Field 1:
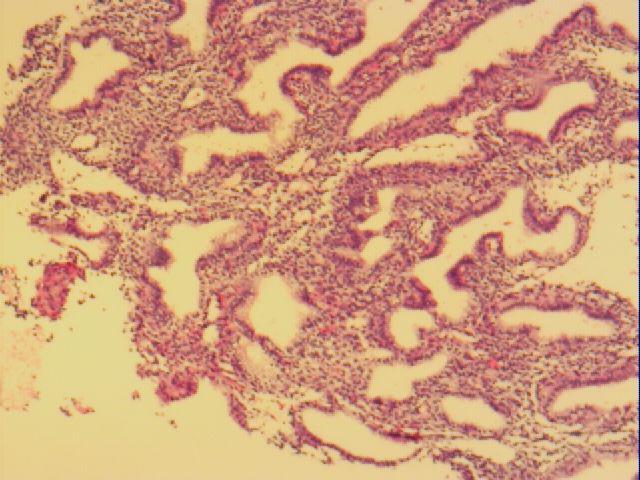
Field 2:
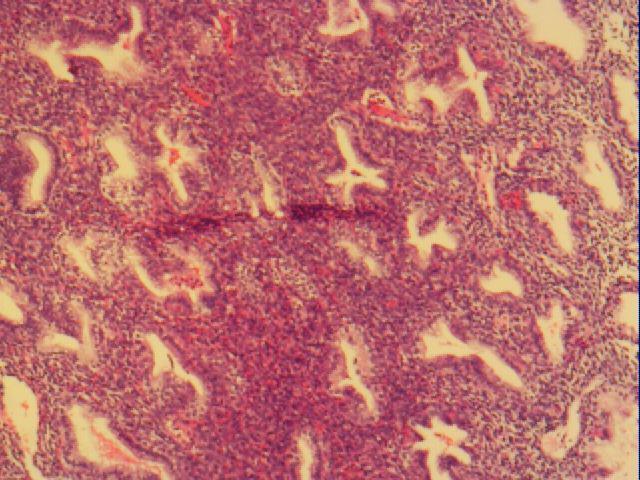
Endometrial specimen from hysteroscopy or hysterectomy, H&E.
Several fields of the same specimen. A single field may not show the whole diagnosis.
The tissue shows normal endometrium, secretory (luteal) phase.